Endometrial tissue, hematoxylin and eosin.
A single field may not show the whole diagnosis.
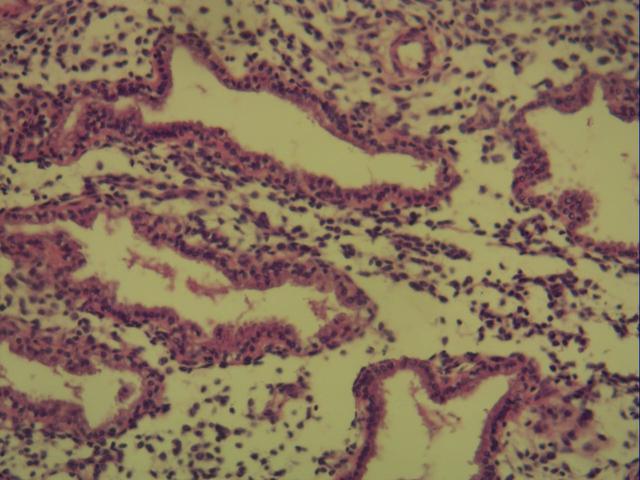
Impression: secretory-phase endometrium.